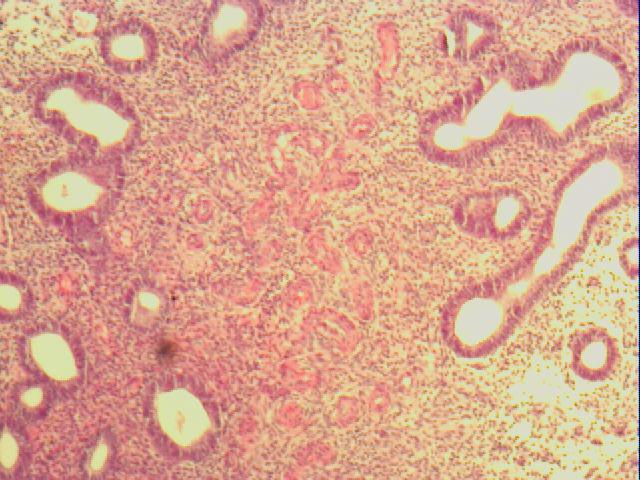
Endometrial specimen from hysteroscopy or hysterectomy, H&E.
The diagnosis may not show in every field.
Diagnosis: proliferative-phase endometrium.